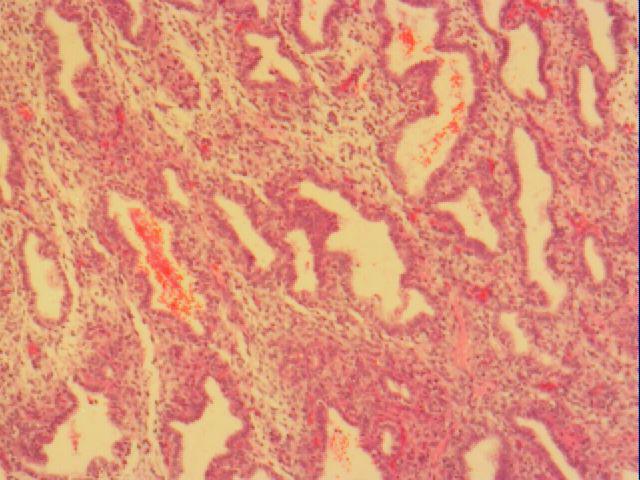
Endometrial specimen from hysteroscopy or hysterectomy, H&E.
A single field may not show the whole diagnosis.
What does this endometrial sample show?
Normal endometrium, secretory (luteal) phase.